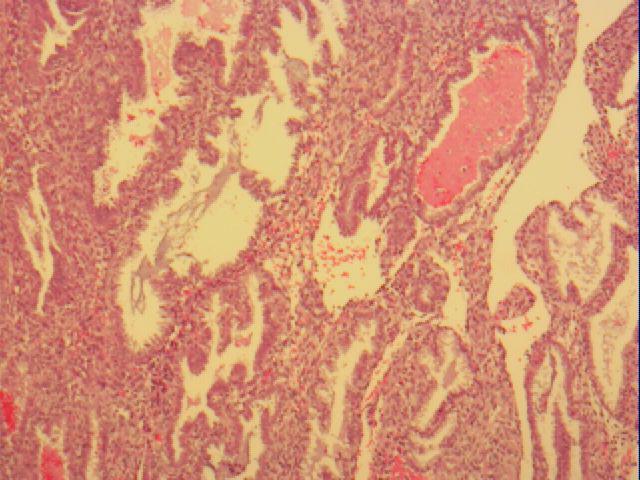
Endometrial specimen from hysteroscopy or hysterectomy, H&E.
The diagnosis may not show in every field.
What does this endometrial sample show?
Normal endometrium, secretory (luteal) phase.